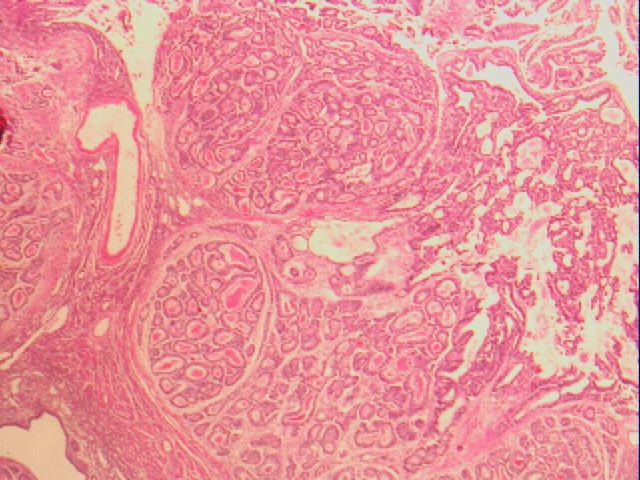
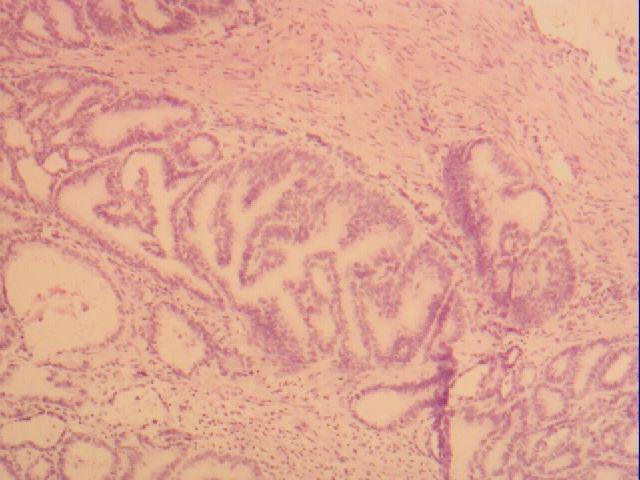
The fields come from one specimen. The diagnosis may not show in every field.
Endometrial tissue, hematoxylin and eosin.
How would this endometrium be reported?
Endometrial adenocarcinoma.